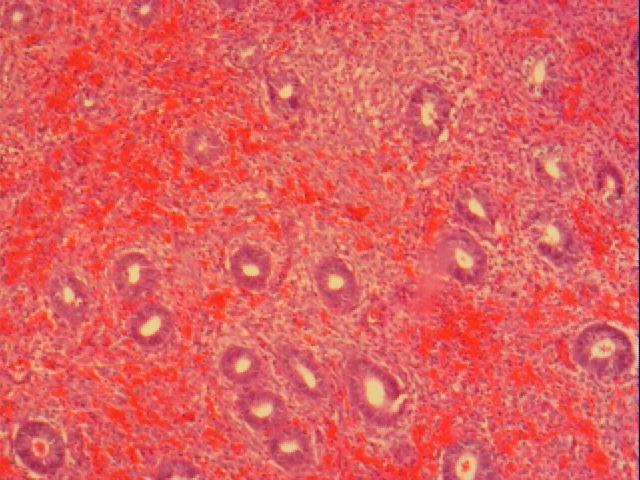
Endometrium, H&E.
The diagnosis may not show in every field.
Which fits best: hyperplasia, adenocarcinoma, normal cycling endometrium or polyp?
Polyp.